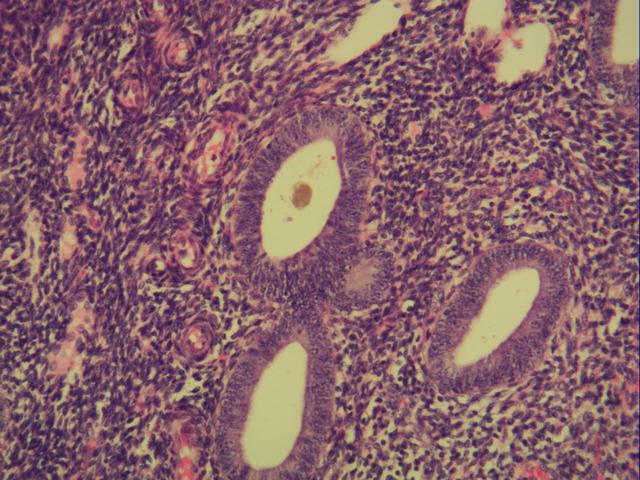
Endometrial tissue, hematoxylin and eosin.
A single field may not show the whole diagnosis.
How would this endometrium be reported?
Endometrial polyp.